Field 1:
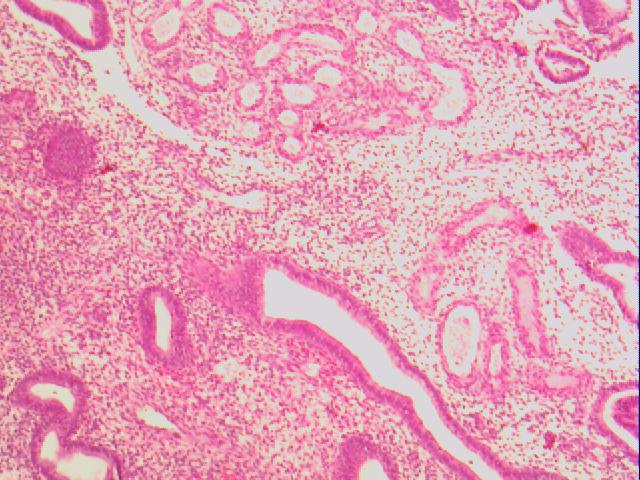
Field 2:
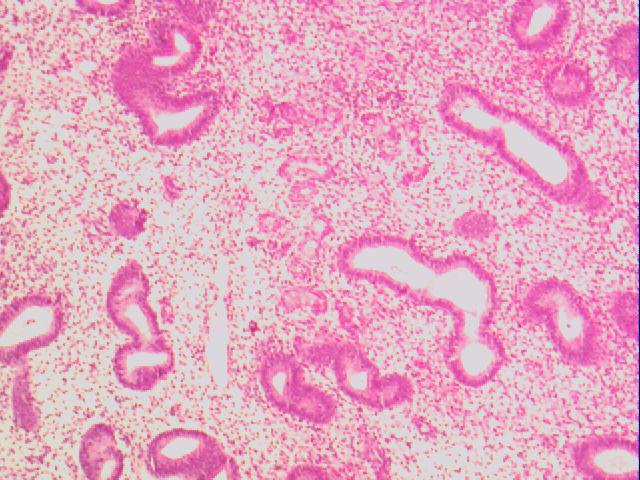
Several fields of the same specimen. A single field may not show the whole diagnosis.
Endometrial specimen from hysteroscopy or hysterectomy, H&E.
Impression: normal endometrium, proliferative (follicular) phase.